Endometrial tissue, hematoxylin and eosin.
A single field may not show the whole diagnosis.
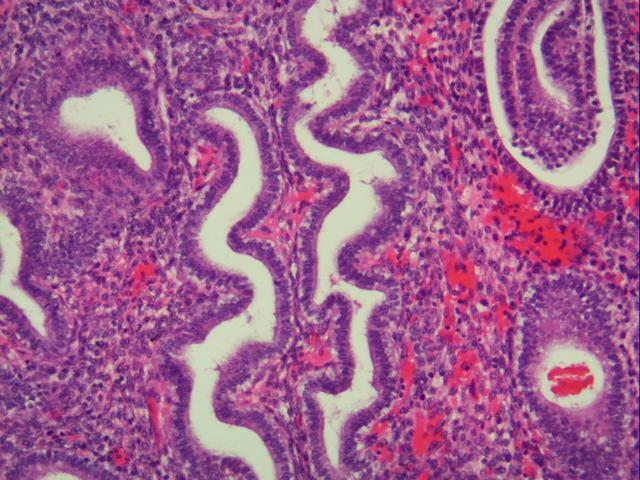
Impression: normal endometrium, secretory (luteal) phase.